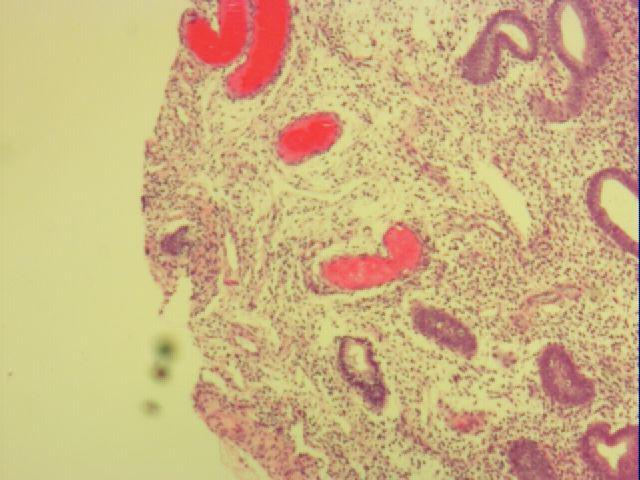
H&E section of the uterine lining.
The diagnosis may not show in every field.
The findings are those of normal endometrium, proliferative (follicular) phase.